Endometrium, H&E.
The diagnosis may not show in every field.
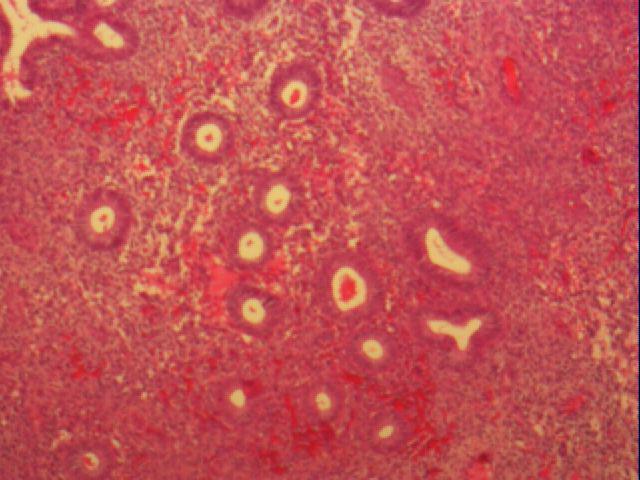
The findings are those of normal endometrium, proliferative (follicular) phase.